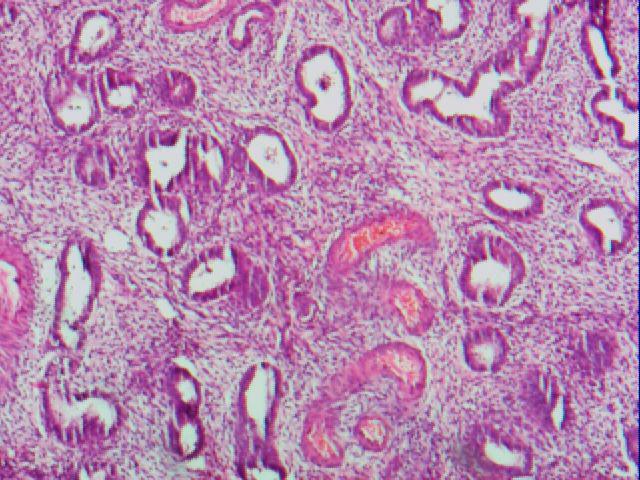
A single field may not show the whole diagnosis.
Endometrium, H&E.
The tissue shows an endometrial polyp.